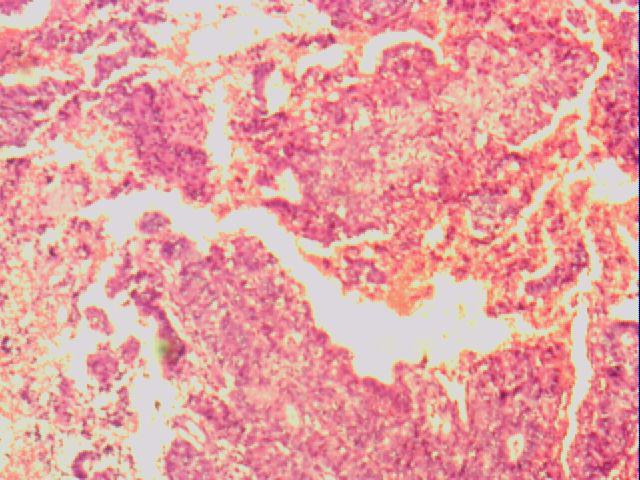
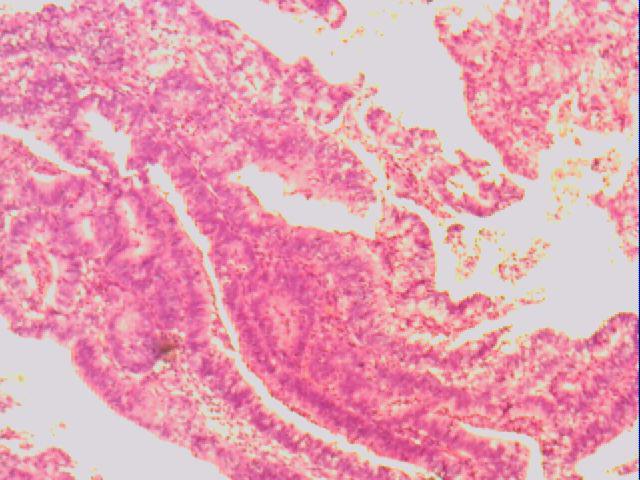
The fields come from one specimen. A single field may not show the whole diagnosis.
Endometrial specimen from hysteroscopy or hysterectomy, H&E.
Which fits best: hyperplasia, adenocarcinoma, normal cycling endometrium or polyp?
Adenocarcinoma.